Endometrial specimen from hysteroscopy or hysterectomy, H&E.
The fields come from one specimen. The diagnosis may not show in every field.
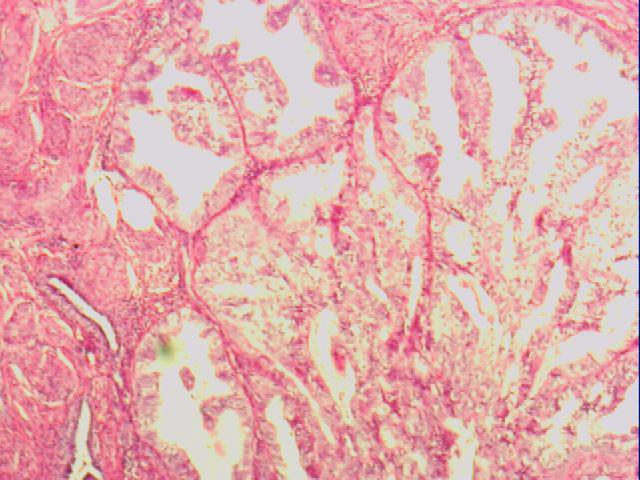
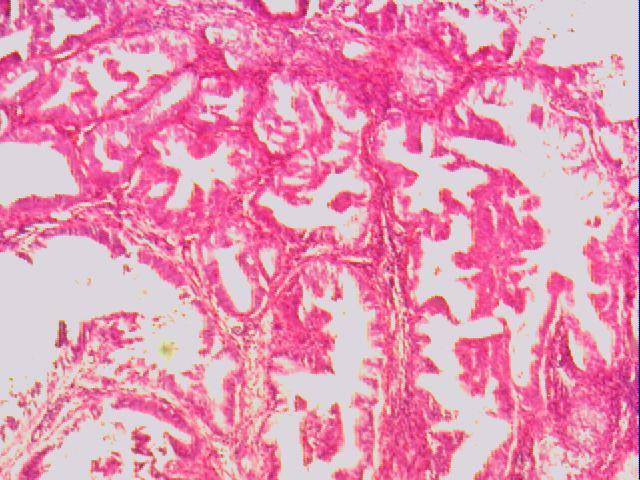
Impression: endometrial adenocarcinoma.